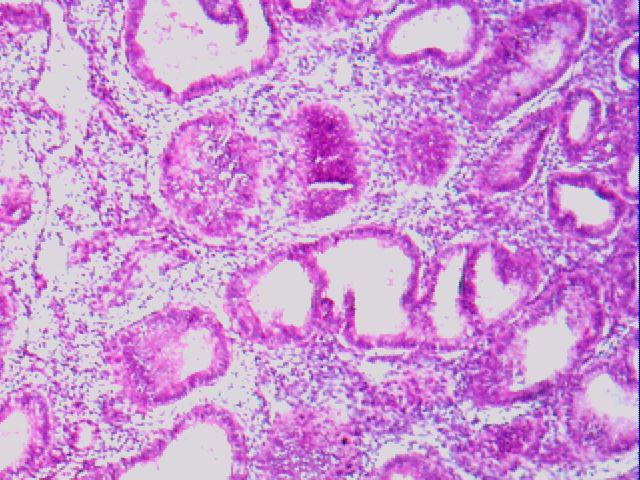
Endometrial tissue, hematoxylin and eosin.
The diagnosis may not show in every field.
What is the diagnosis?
Normal endometrium, secretory (luteal) phase.